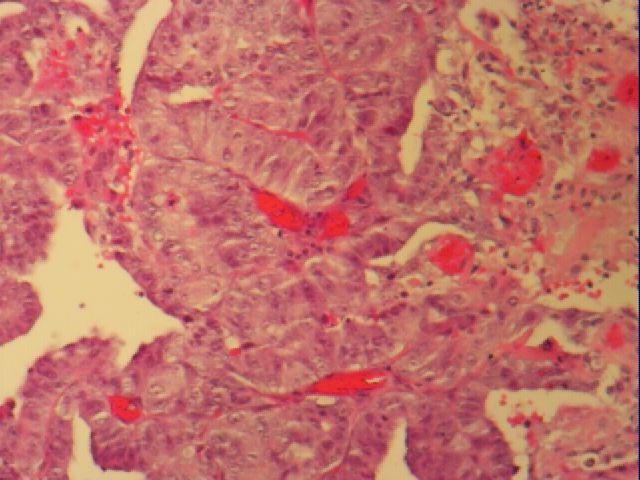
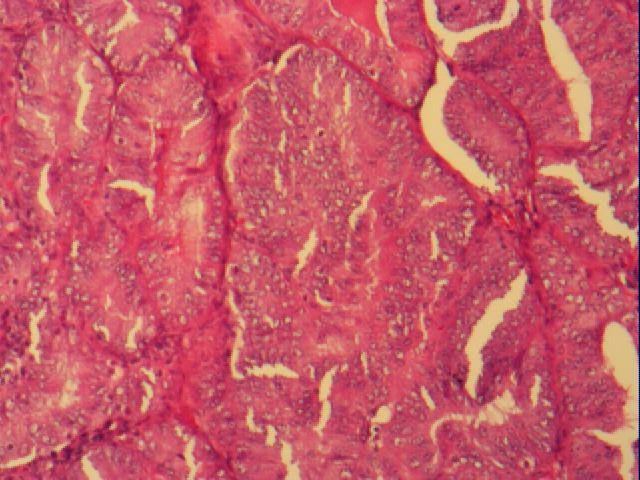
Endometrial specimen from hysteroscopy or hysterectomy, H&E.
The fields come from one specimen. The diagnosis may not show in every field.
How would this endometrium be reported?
Endometrial adenocarcinoma.